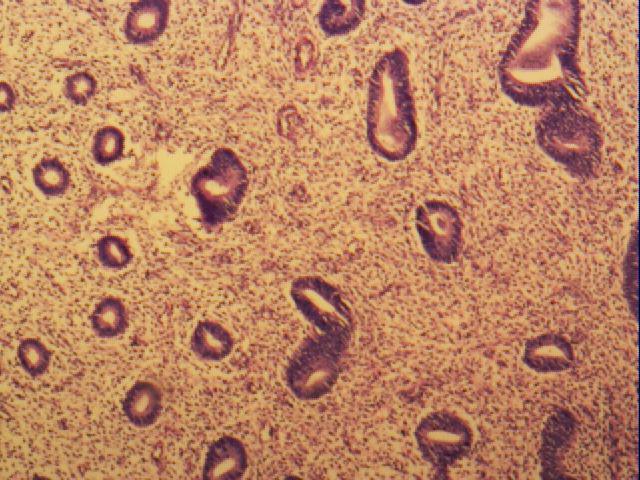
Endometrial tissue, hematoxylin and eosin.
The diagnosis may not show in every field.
Impression: normal endometrium, proliferative (follicular) phase.